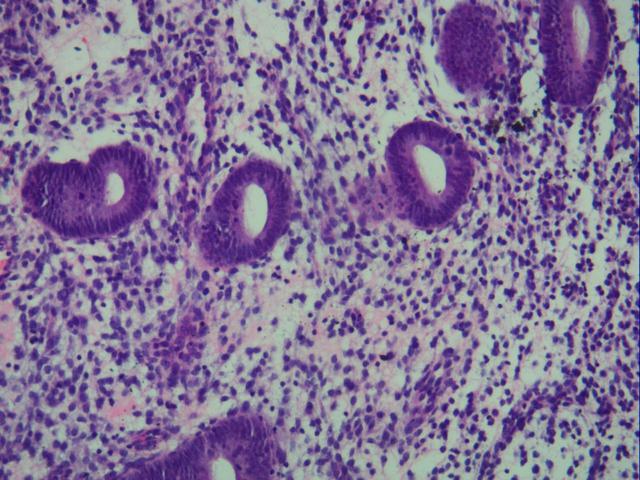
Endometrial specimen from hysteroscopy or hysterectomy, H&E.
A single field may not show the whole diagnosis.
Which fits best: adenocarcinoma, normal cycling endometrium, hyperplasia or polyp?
Normal cycling endometrium.
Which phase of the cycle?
Proliferative.